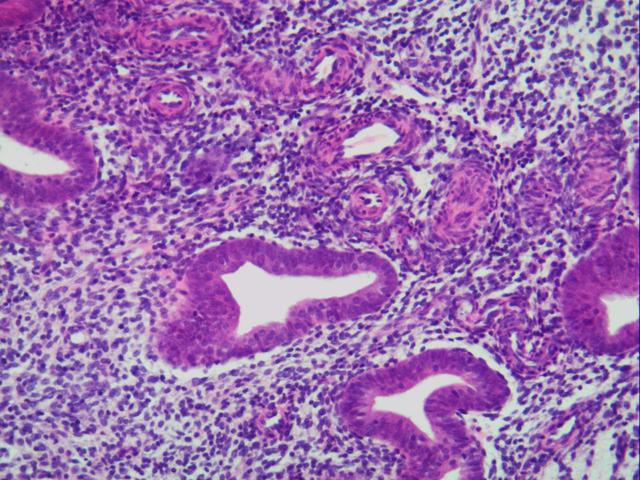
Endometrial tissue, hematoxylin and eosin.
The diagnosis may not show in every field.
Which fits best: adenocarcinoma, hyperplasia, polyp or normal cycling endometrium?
Polyp.